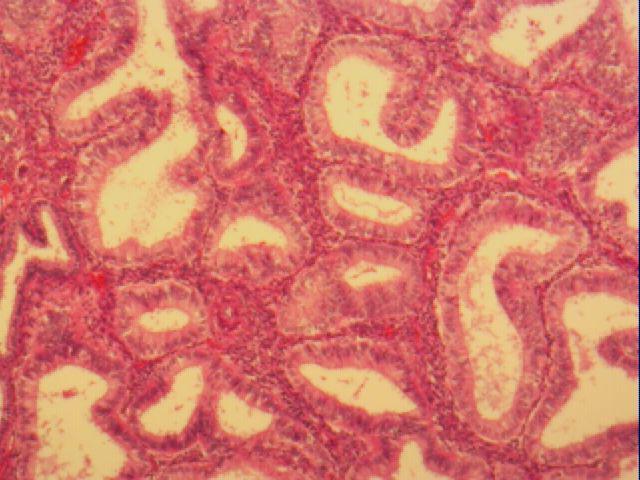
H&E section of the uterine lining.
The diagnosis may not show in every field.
Impression: normal secretory endometrium.